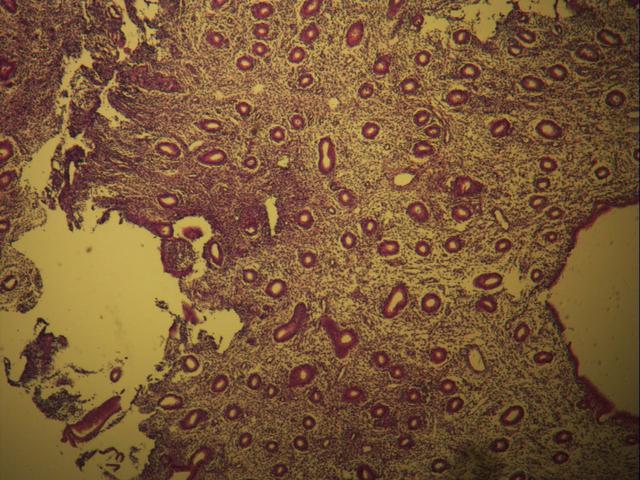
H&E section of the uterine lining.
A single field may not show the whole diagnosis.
Appearances are of proliferative-phase endometrium.